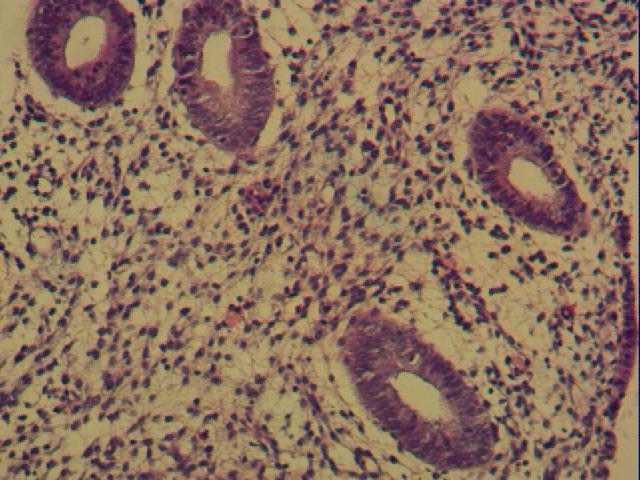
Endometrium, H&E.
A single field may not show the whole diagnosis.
Impression: proliferative-phase endometrium.